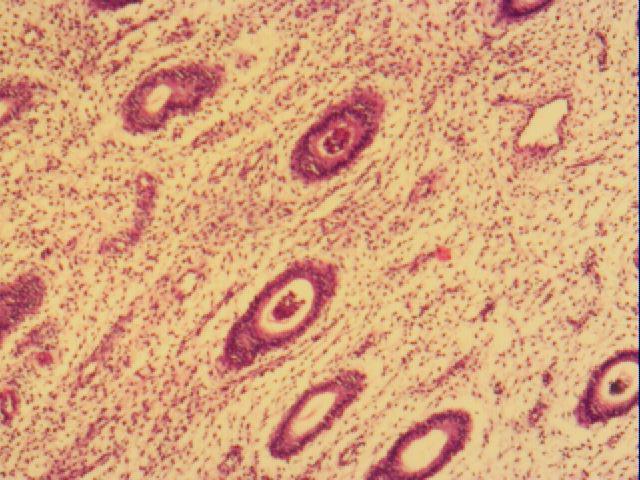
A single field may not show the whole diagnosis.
Endometrial tissue, hematoxylin and eosin.
Diagnosis: normal endometrium, proliferative (follicular) phase.